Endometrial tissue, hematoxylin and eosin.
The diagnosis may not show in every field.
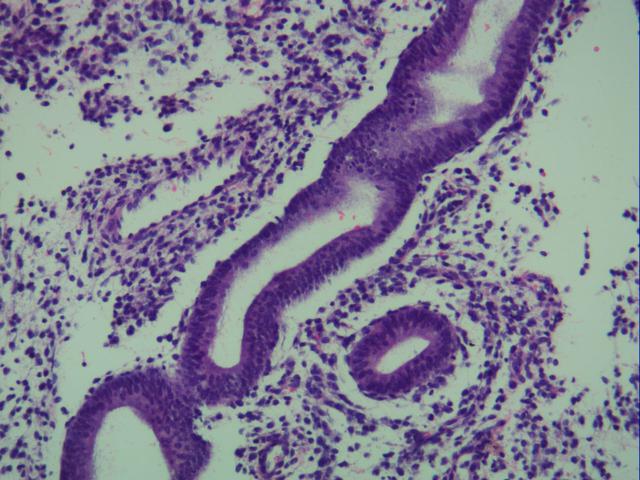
Diagnosis: proliferative-phase endometrium.